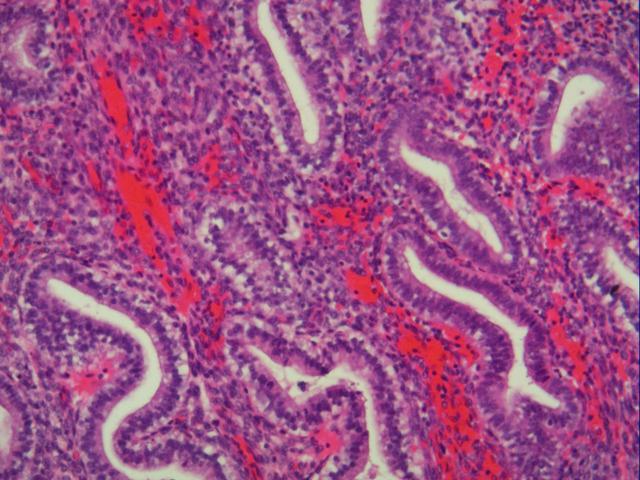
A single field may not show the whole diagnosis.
H&E section of the uterine lining.
Diagnosis: normal endometrium, secretory (luteal) phase.